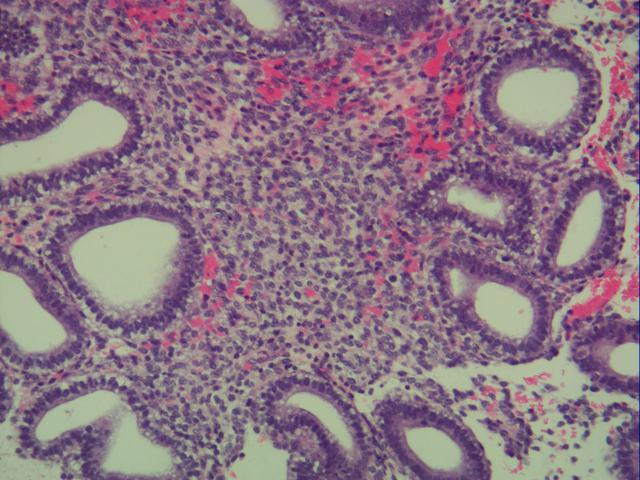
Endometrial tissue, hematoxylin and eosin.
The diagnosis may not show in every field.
Appearances are of secretory-phase endometrium.